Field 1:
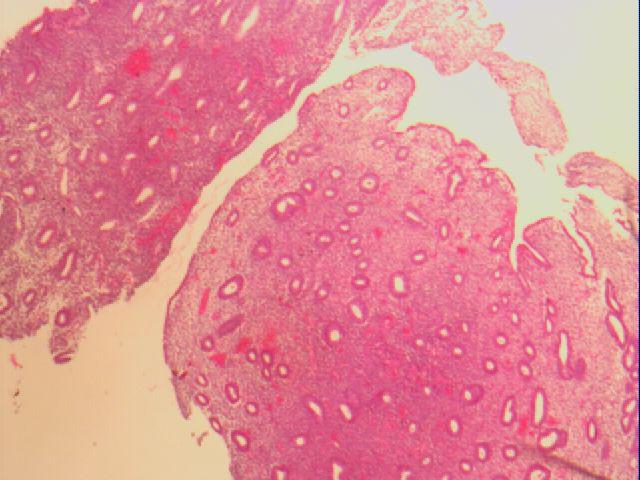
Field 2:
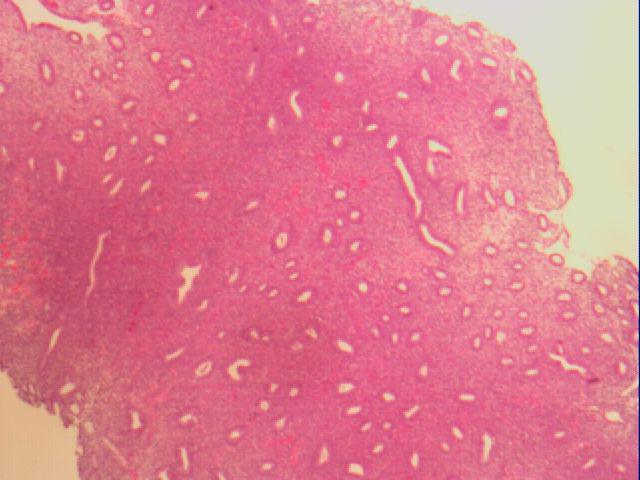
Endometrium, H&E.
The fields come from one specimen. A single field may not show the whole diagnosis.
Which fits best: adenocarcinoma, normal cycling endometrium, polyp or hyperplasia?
Polyp.